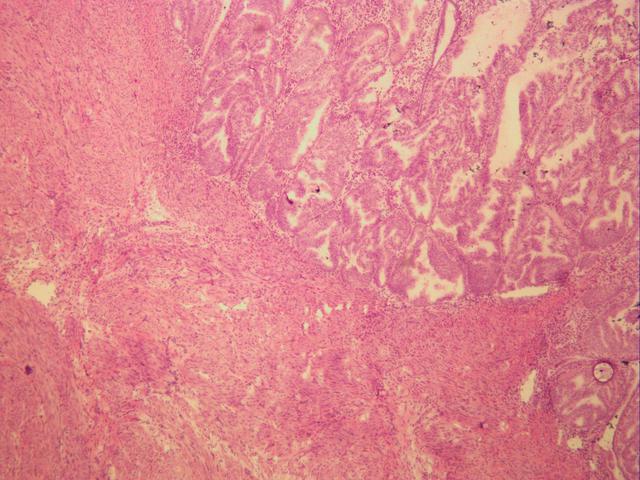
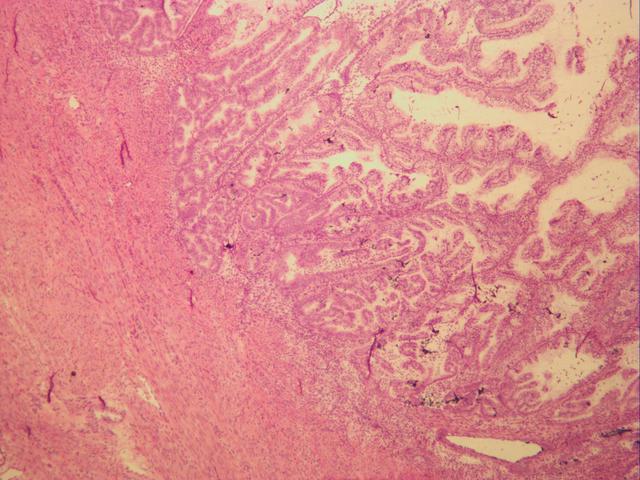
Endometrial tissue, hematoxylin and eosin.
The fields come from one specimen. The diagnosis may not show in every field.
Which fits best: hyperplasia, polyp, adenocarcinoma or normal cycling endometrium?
Adenocarcinoma.